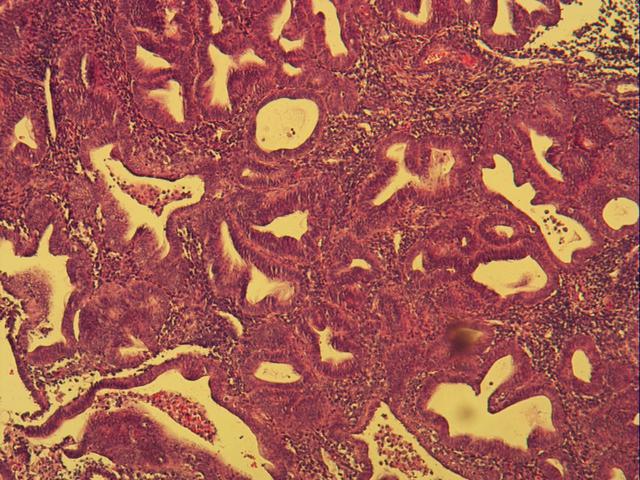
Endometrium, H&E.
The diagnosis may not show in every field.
Impression: endometrial hyperplasia, complex pattern.